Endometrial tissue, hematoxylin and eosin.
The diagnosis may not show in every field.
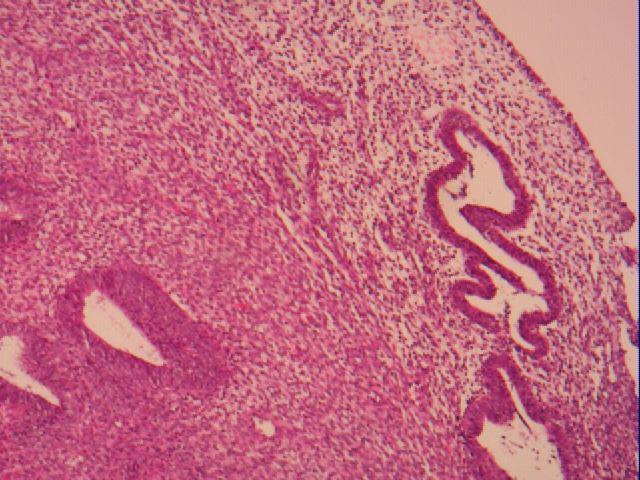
Impression: benign endometrial polyp.